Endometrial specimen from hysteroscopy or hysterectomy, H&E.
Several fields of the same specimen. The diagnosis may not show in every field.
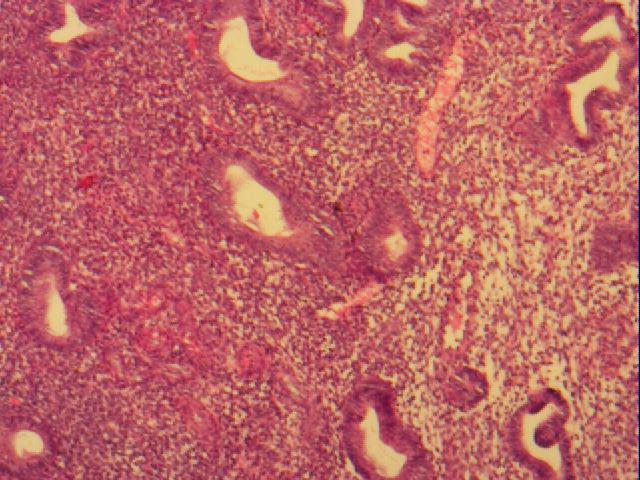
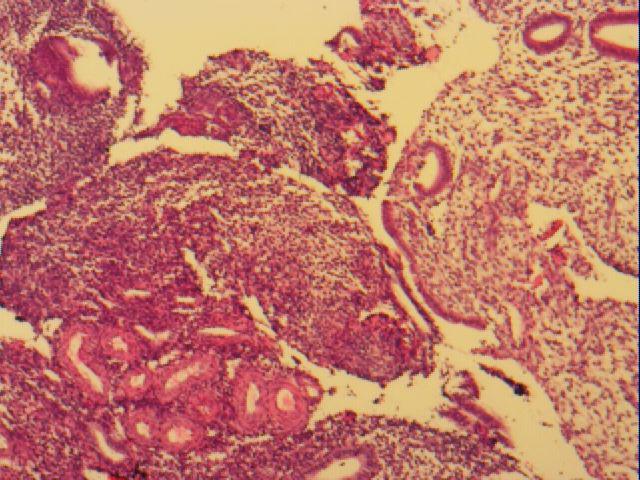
Impression: normal endometrium, proliferative (follicular) phase.